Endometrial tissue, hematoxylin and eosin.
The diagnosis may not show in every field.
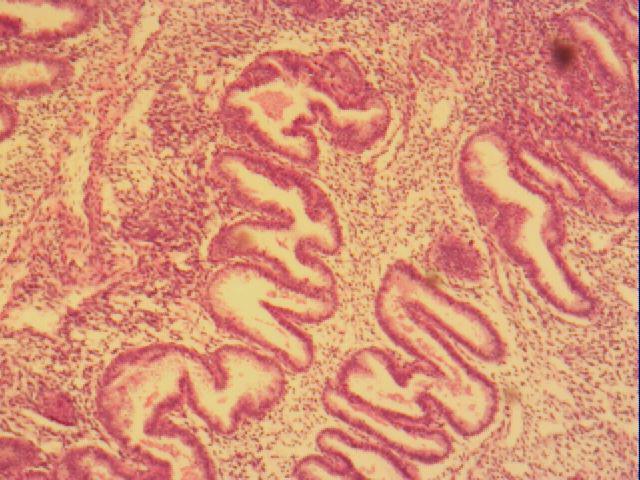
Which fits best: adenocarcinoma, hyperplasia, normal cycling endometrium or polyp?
Normal cycling endometrium.
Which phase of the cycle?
Secretory.